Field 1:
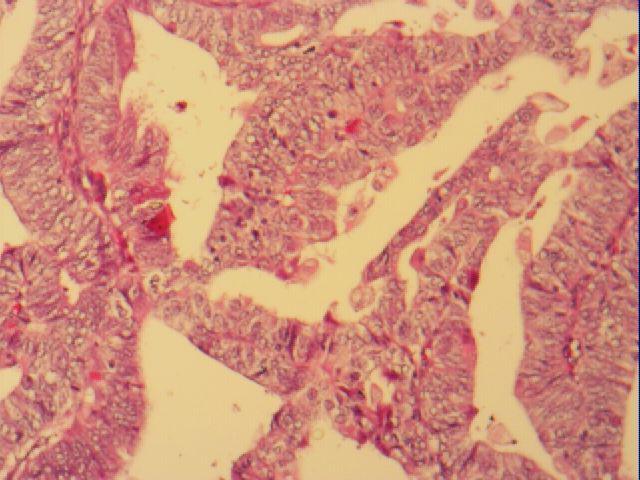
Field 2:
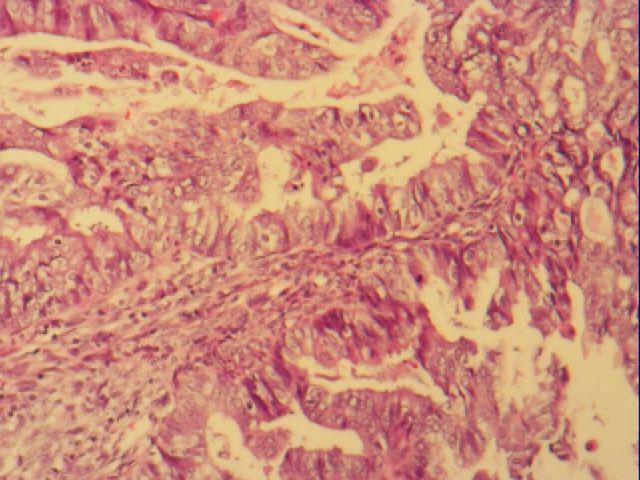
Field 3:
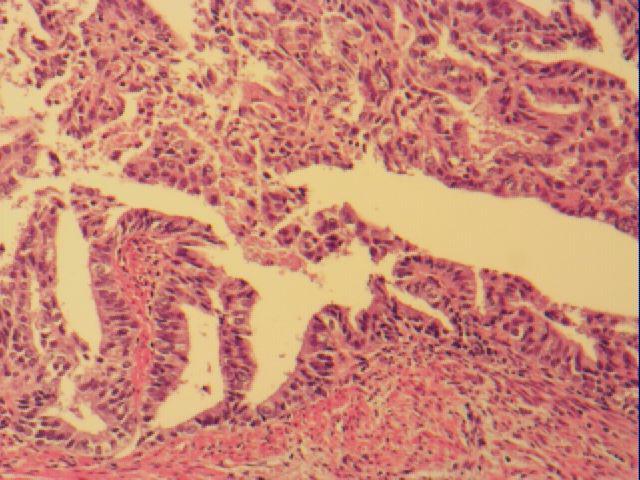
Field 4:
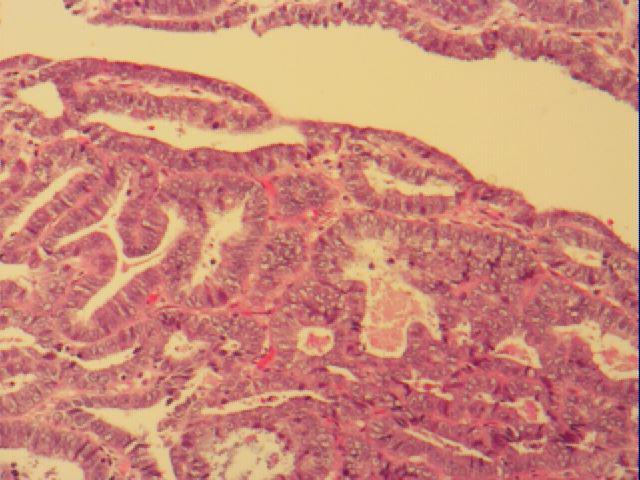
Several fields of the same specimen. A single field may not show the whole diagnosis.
Endometrium, H&E.
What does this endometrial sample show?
Adenocarcinoma of the endometrium.